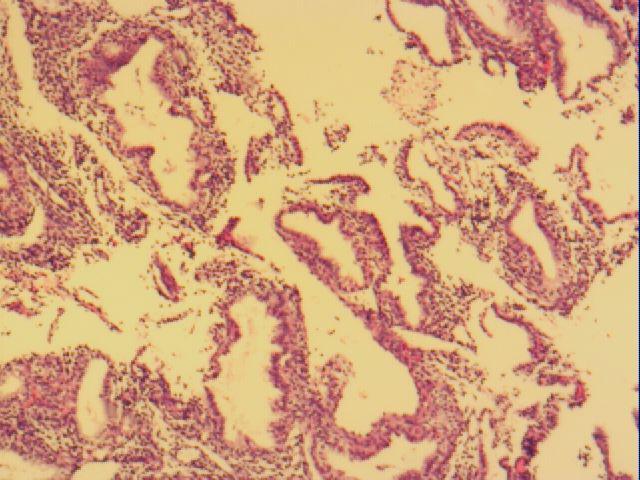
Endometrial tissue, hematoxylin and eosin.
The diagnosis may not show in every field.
Diagnosis: secretory-phase endometrium.